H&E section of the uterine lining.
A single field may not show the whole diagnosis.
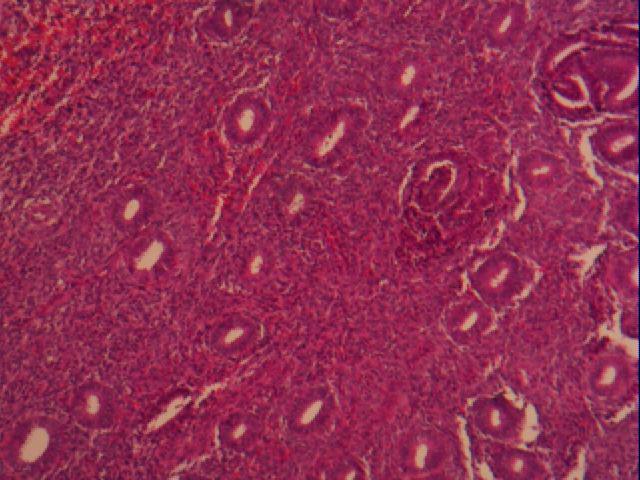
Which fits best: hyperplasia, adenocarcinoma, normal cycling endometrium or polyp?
Normal cycling endometrium.
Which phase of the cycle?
Proliferative.